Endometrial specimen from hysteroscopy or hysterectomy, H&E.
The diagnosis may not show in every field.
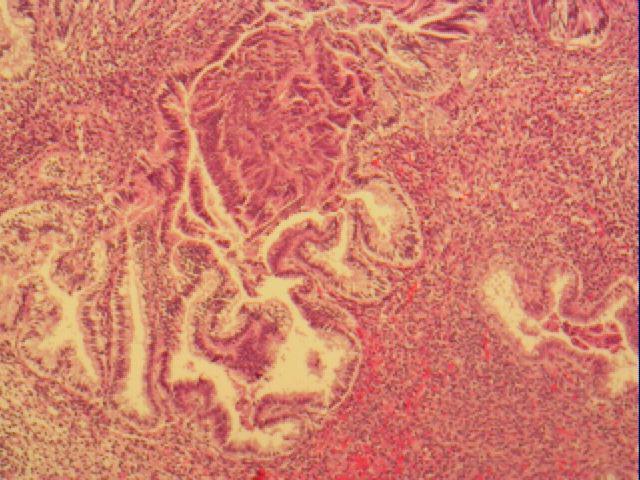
Impression: normal secretory endometrium.